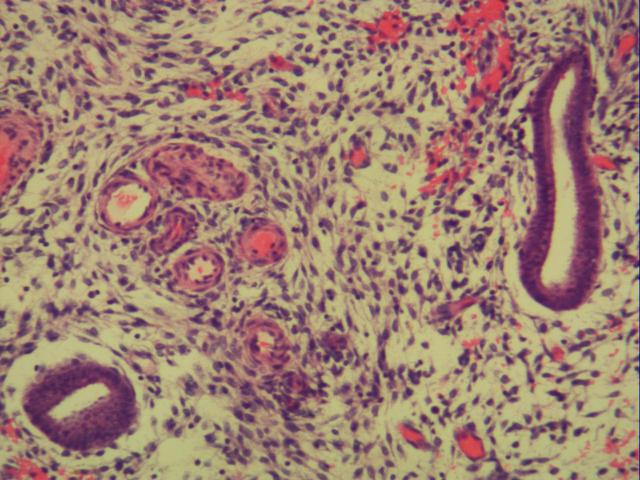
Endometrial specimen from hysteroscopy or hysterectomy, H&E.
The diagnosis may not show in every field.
Impression: endometrial polyp.